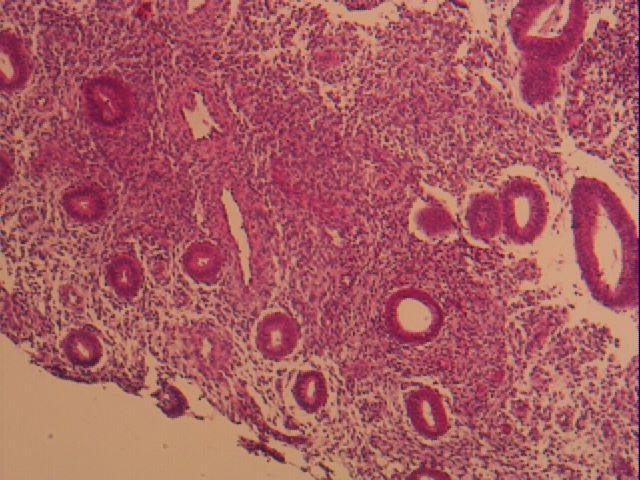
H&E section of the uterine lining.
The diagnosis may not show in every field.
Impression: normal proliferative endometrium.